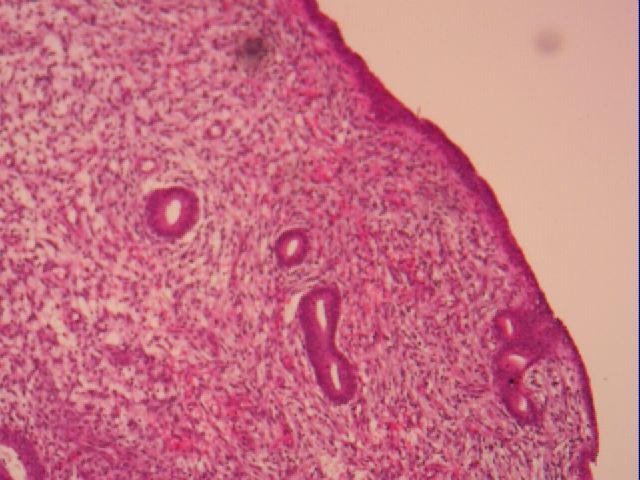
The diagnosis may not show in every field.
Endometrium, H&E.
Diagnosis: endometrial polyp.